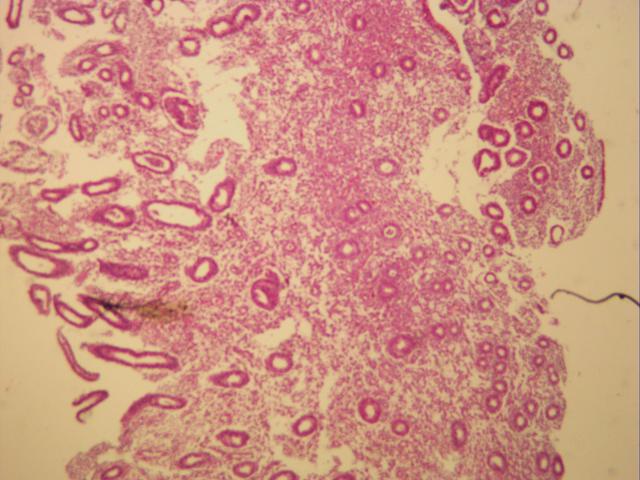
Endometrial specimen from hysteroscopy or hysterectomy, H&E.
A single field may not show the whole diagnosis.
Impression: normal endometrium, proliferative (follicular) phase.